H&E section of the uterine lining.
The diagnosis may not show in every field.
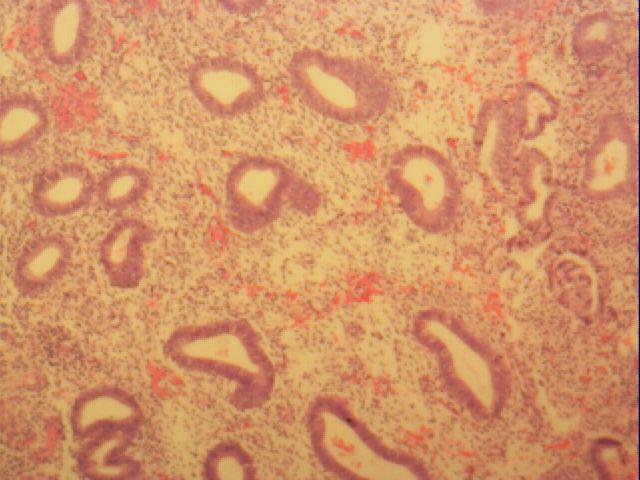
Impression: proliferative-phase endometrium.